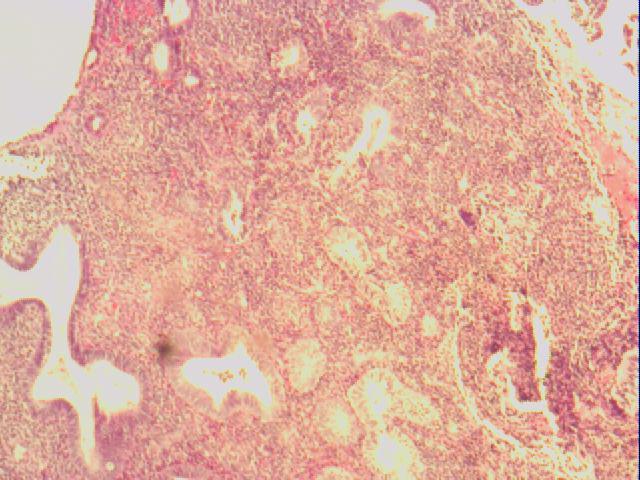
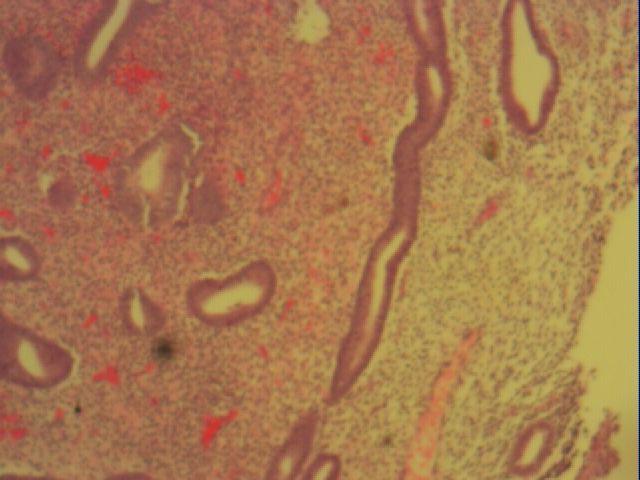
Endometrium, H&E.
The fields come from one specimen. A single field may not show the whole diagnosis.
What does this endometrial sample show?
Endometrial polyp.